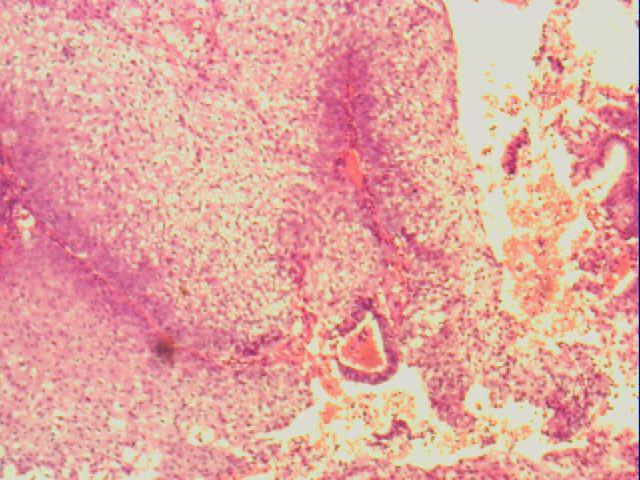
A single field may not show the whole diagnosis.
Endometrial specimen from hysteroscopy or hysterectomy, H&E.
Diagnosis: adenocarcinoma of the endometrium.